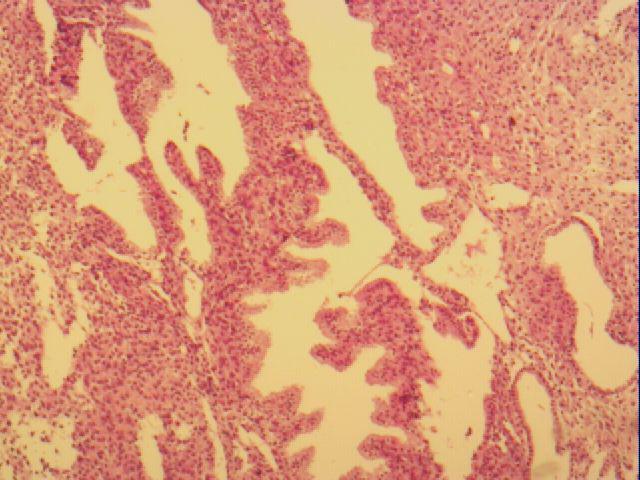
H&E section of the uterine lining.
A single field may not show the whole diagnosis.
Appearances are of normal endometrium, secretory (luteal) phase.